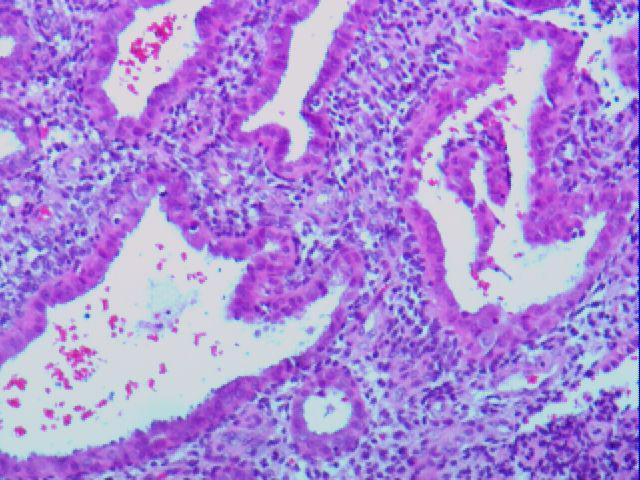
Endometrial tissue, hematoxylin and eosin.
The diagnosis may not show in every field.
The findings are those of normal endometrium, secretory (luteal) phase.